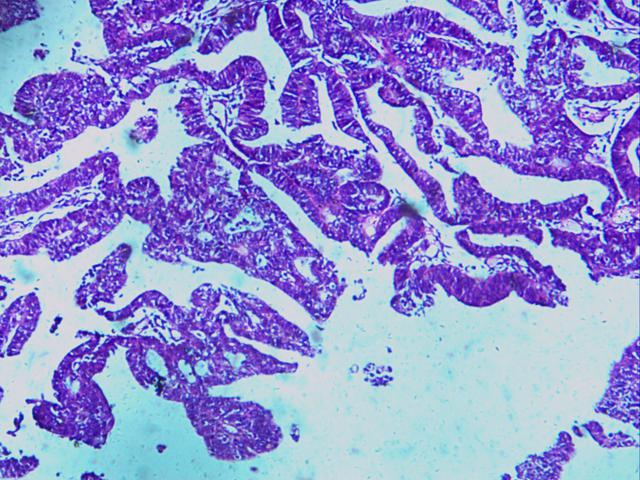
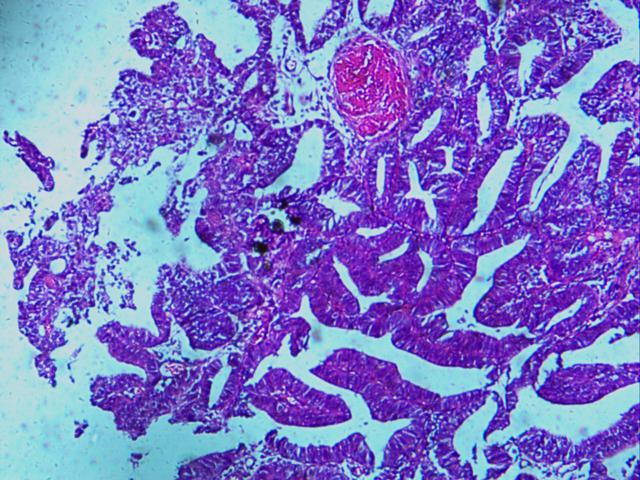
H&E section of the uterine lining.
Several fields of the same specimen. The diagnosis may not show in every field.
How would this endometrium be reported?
Adenocarcinoma of the endometrium.